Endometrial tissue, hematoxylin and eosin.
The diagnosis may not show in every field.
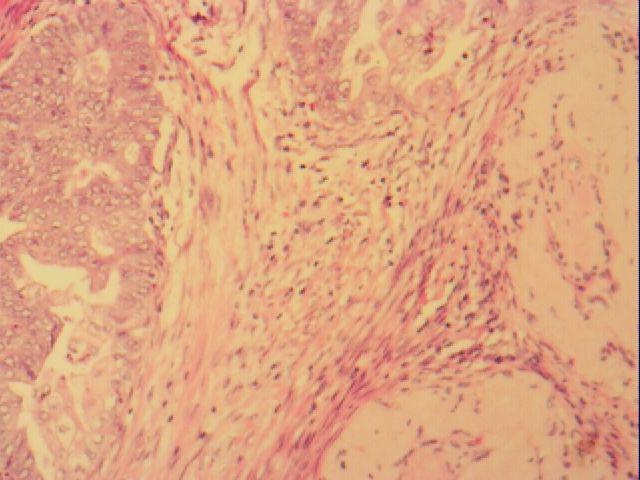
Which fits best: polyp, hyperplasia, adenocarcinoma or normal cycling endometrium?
Adenocarcinoma.